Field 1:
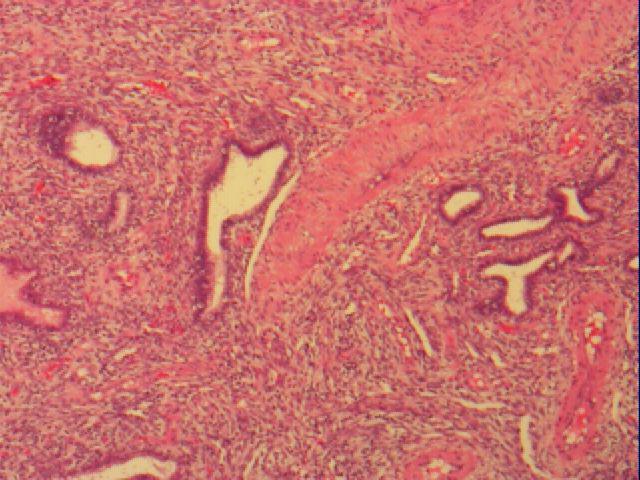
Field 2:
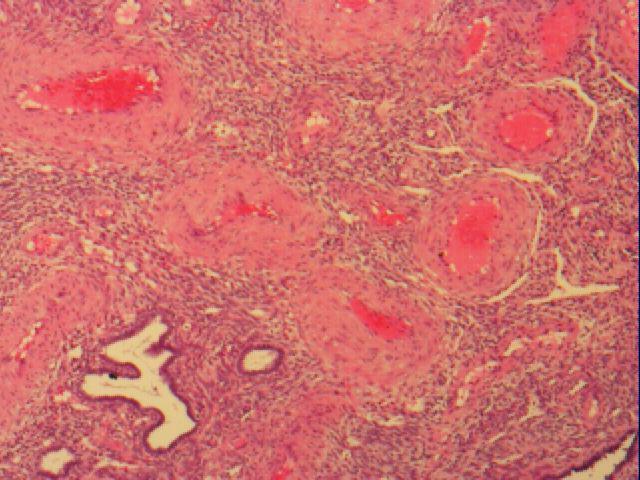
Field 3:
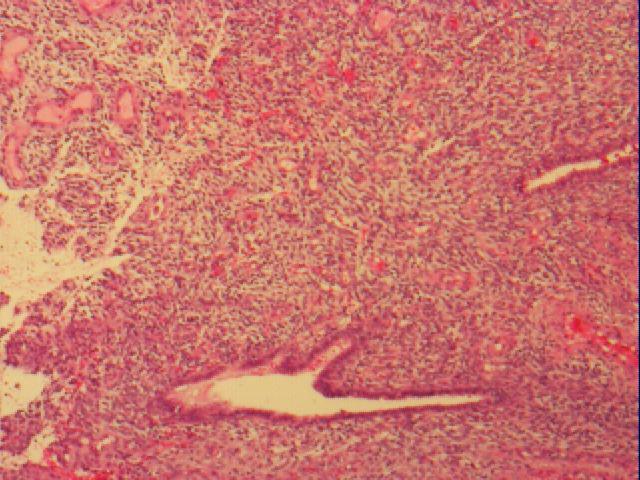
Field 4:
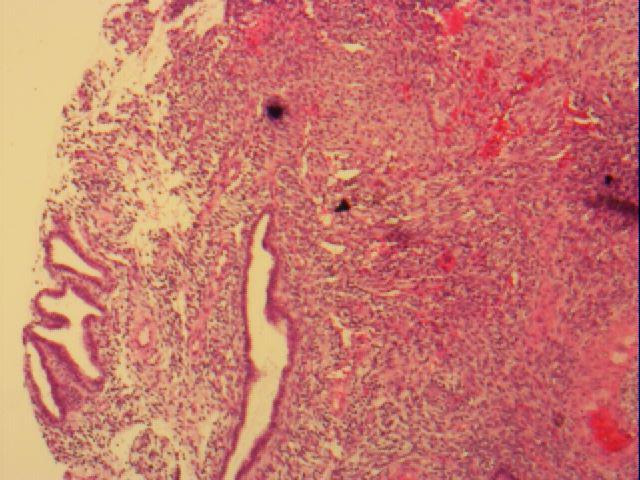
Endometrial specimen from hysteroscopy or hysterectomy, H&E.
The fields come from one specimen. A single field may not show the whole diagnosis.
Appearances are of an endometrial polyp.